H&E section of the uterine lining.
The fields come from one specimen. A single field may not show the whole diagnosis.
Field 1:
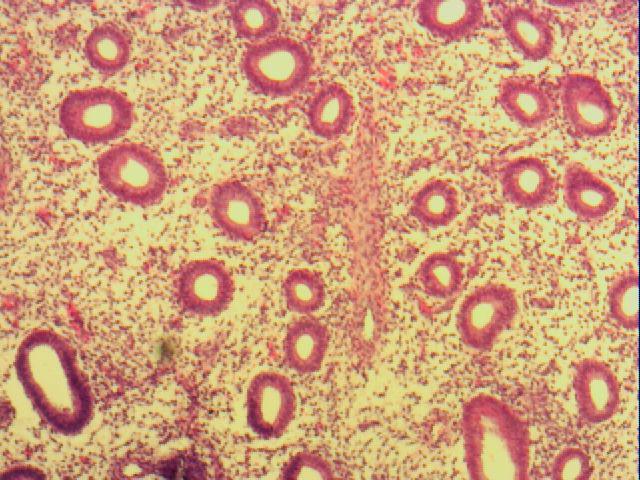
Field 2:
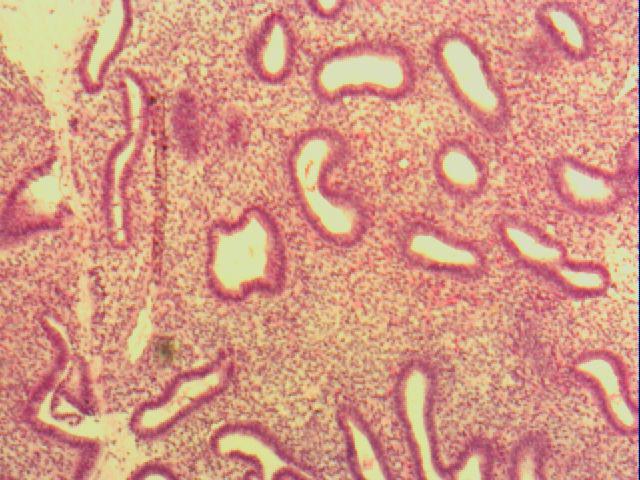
Diagnosis: endometrial polyp.